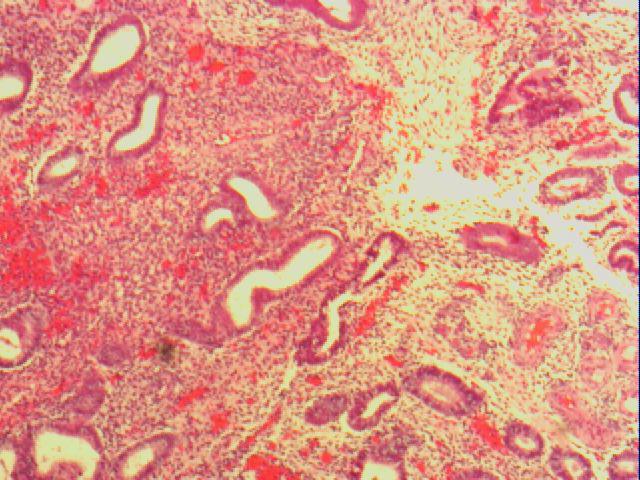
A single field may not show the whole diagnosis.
Endometrium, H&E.
The tissue shows an endometrial polyp.